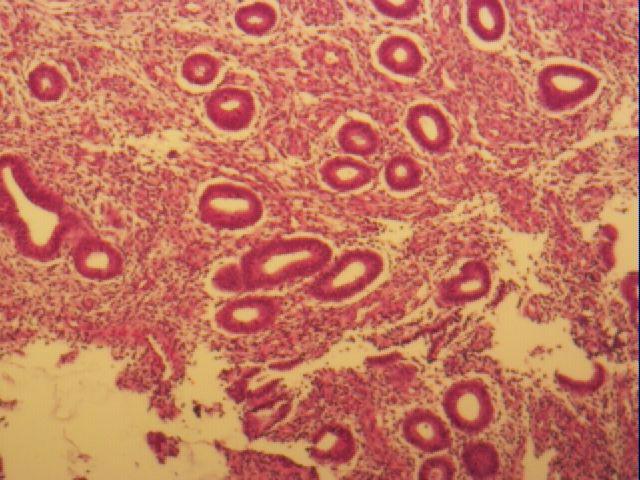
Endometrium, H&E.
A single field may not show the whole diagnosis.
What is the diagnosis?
Normal endometrium, proliferative (follicular) phase.